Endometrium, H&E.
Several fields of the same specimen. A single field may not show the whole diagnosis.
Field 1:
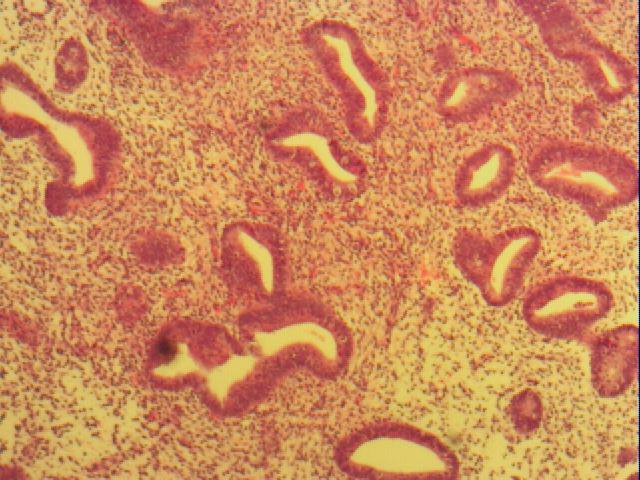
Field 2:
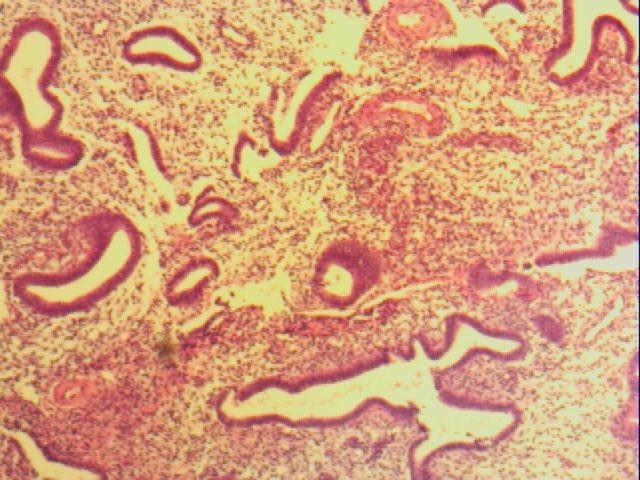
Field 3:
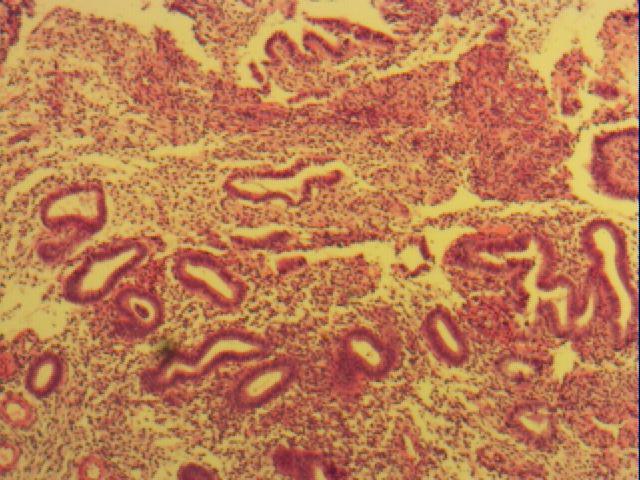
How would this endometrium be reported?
Benign endometrial polyp.